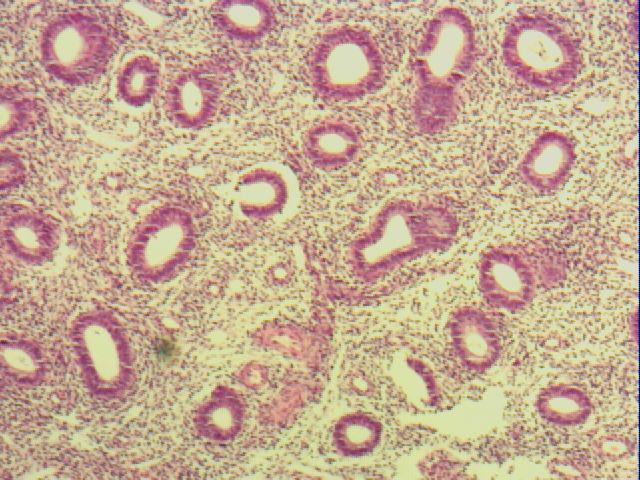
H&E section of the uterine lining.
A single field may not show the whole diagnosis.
Diagnosis: normal endometrium, proliferative (follicular) phase.